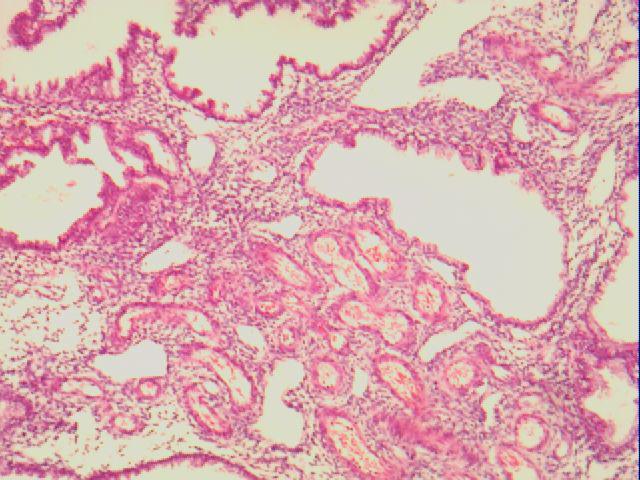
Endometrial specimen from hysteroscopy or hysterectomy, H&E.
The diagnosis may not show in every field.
The tissue shows normal secretory endometrium.